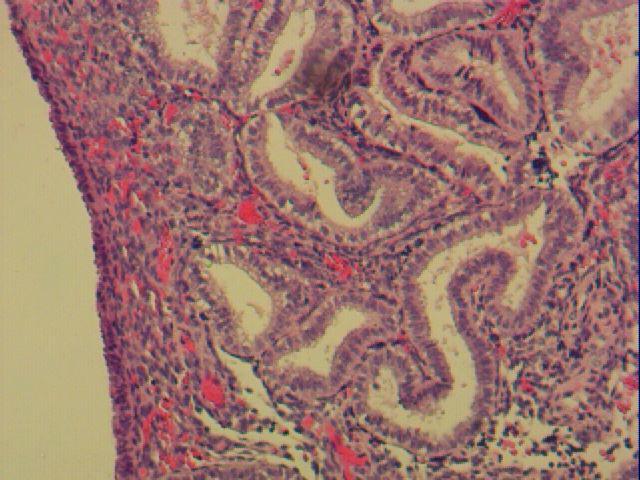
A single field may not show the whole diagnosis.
Endometrium, H&E.
Appearances are of normal endometrium, secretory (luteal) phase.